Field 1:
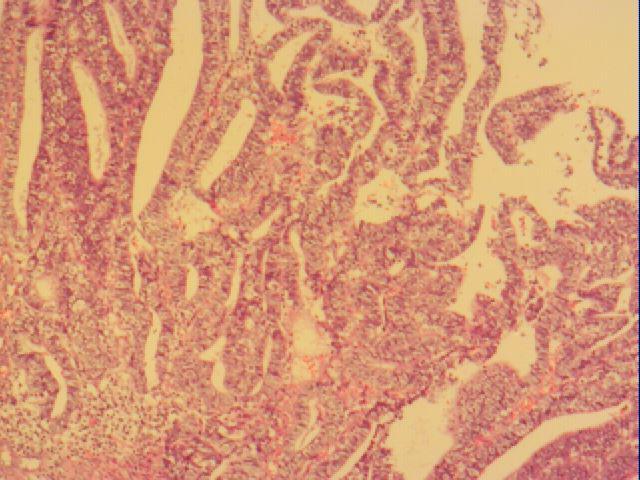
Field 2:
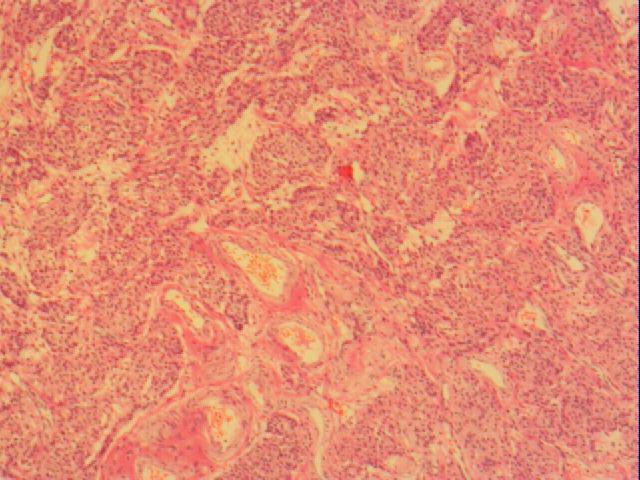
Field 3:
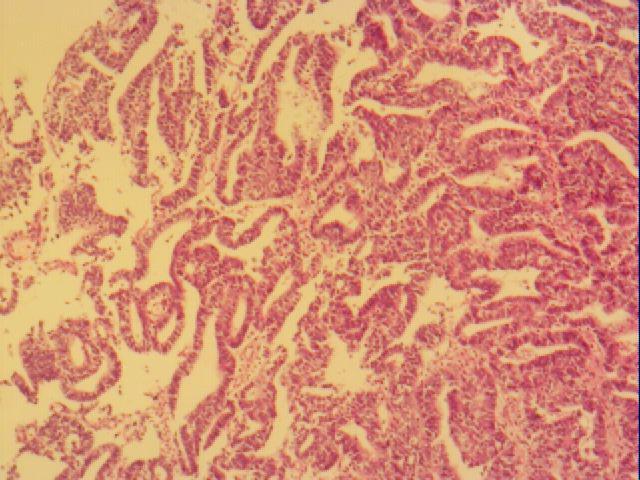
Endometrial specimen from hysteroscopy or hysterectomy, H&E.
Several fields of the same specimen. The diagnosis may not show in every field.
Impression: adenocarcinoma of the endometrium.